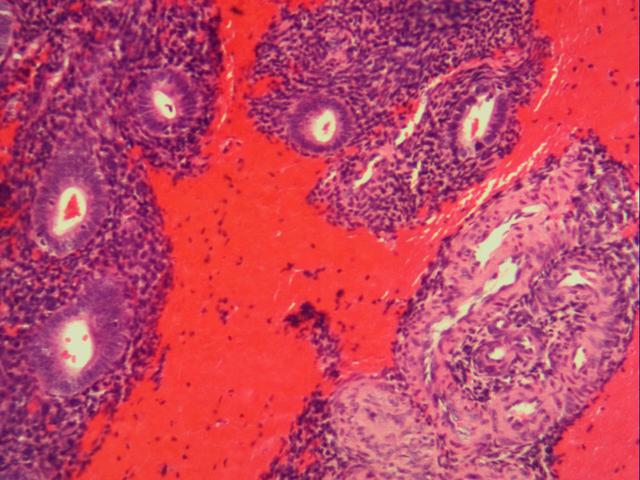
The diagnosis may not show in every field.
Endometrium, H&E.
Impression: endometrial polyp.